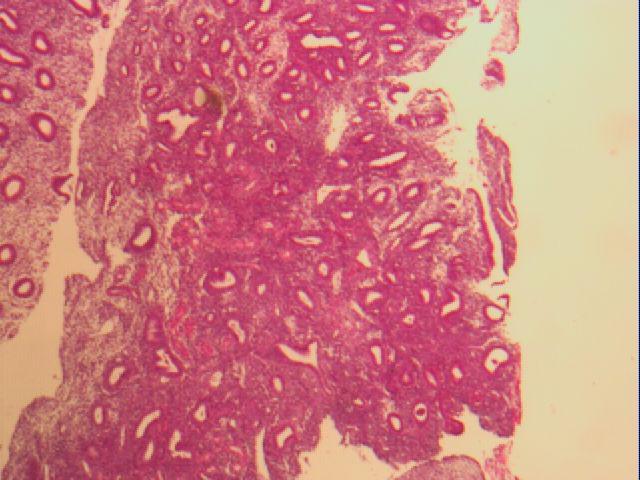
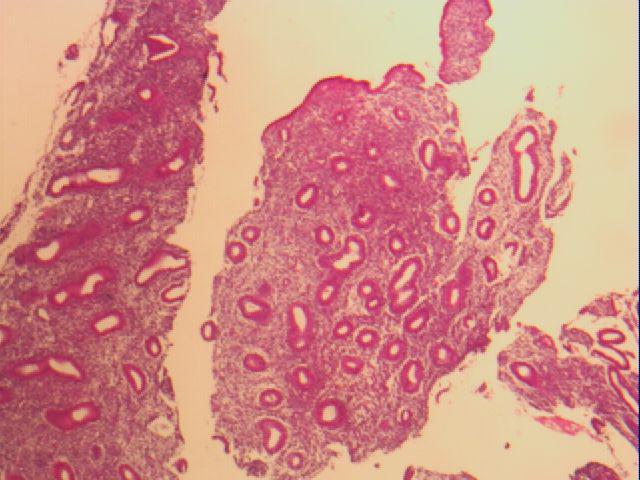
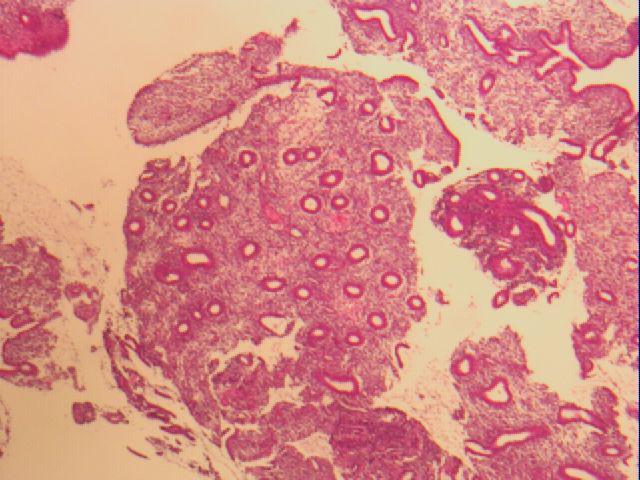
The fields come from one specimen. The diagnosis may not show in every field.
Endometrial specimen from hysteroscopy or hysterectomy, H&E.
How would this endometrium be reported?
Endometrial polyp.